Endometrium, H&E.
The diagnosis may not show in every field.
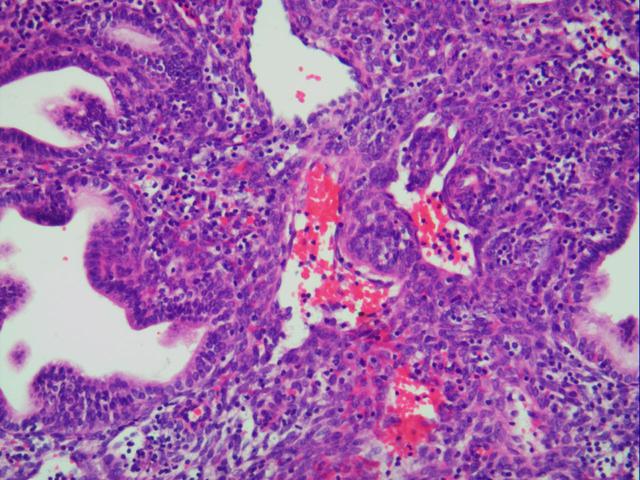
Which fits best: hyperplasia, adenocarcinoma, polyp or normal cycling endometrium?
Polyp.